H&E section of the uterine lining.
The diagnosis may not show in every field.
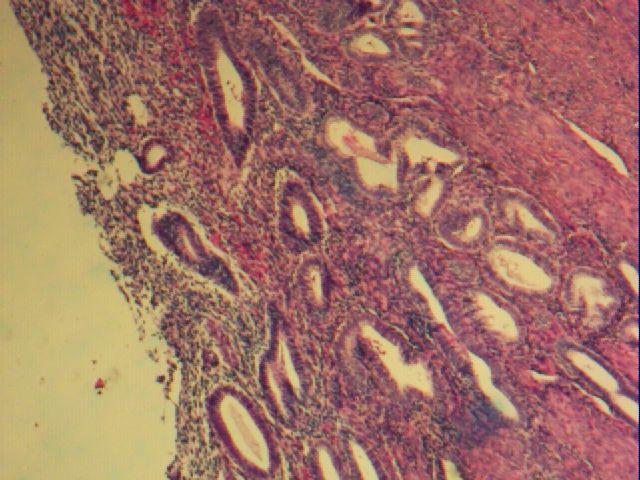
Diagnosis: normal endometrium, proliferative (follicular) phase.